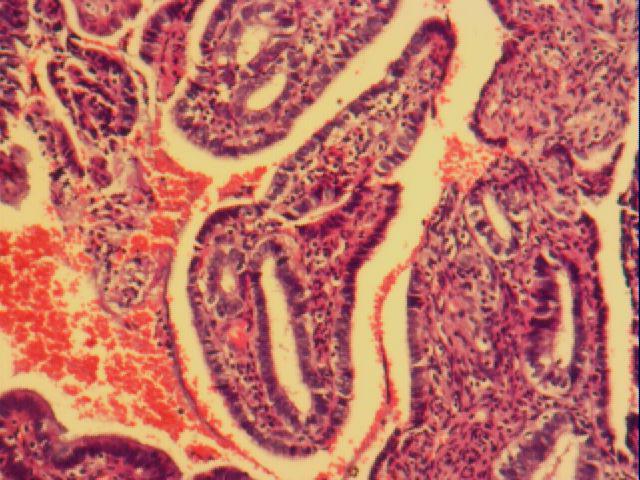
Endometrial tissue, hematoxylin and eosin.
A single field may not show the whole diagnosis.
Diagnosis: complex endometrial hyperplasia.